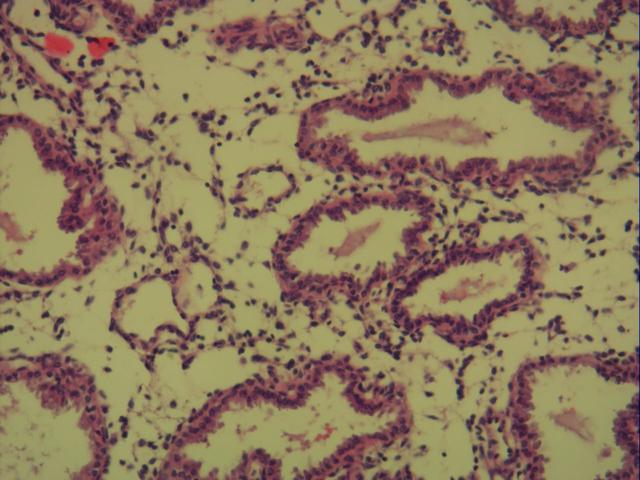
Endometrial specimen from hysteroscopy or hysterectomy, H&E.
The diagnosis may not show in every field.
Impression: normal secretory endometrium.